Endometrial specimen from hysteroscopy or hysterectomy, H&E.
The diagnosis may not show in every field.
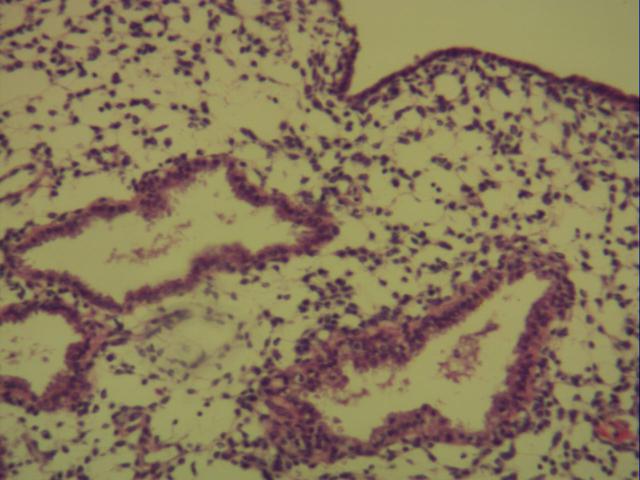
Diagnosis: normal endometrium, secretory (luteal) phase.